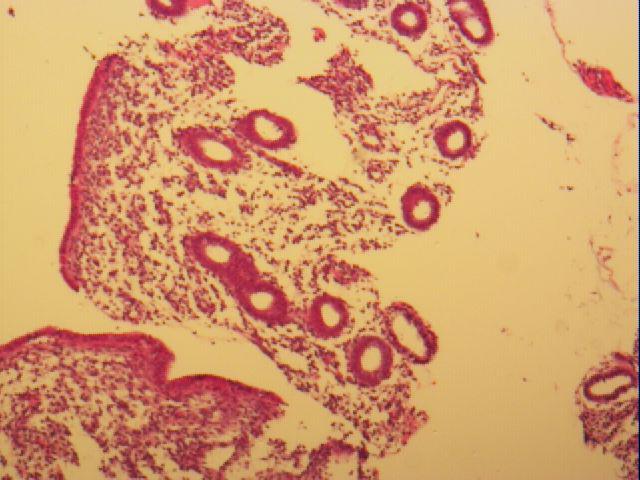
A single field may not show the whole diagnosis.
Endometrial tissue, hematoxylin and eosin.
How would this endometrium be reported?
Normal endometrium, proliferative (follicular) phase.